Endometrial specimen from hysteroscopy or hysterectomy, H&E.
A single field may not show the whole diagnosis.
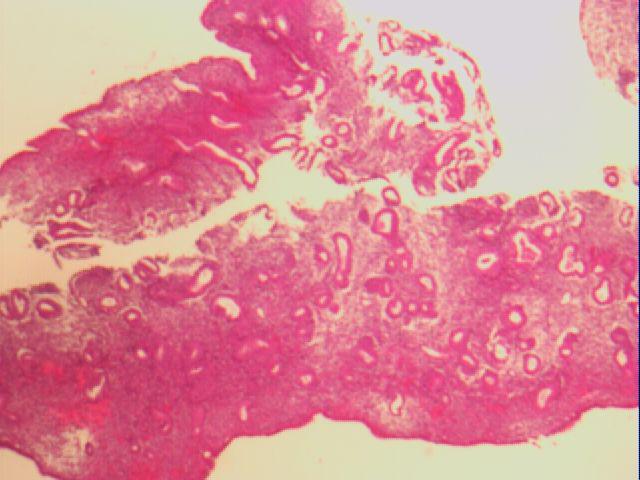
Impression: normal proliferative endometrium.